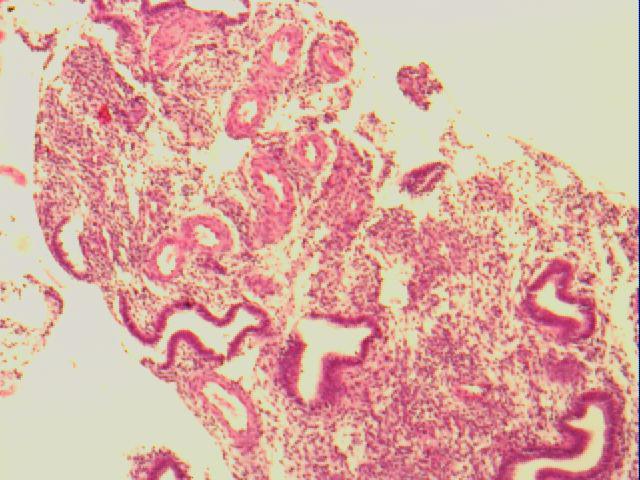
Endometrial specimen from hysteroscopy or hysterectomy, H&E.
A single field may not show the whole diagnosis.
Appearances are of an endometrial polyp.